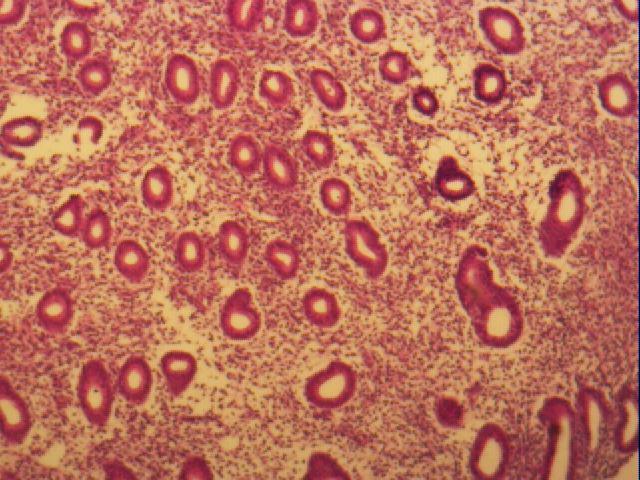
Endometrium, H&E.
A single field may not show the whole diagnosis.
Diagnosis: normal endometrium, proliferative (follicular) phase.